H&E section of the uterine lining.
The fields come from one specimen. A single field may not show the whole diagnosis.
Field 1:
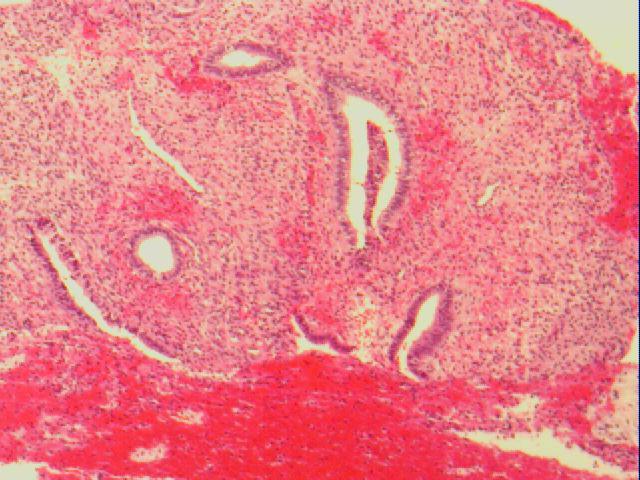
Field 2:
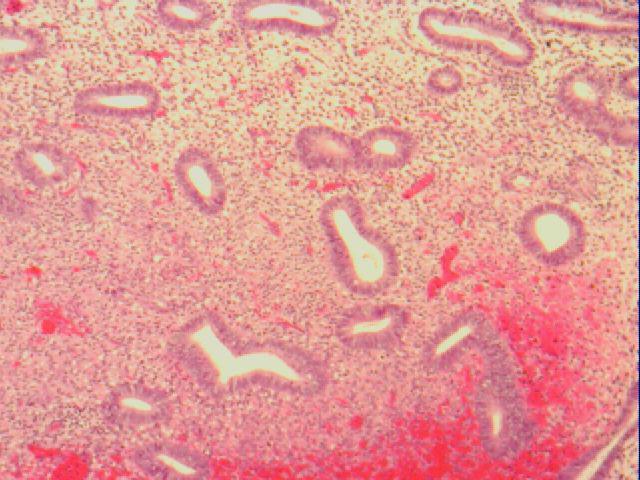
The findings are those of normal endometrium, proliferative (follicular) phase.